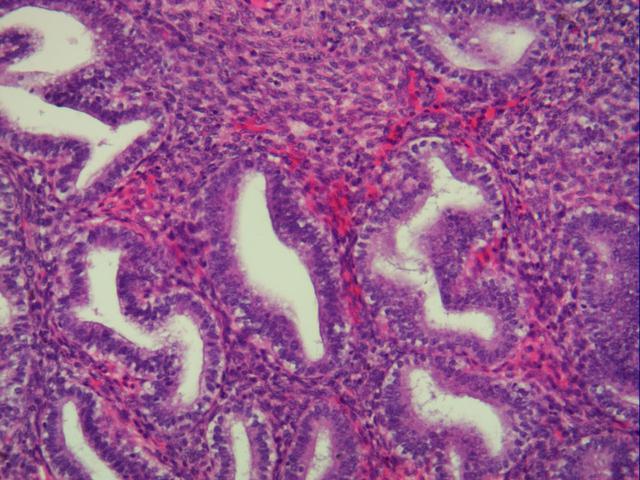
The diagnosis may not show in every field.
Endometrial specimen from hysteroscopy or hysterectomy, H&E.
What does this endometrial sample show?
Secretory-phase endometrium.